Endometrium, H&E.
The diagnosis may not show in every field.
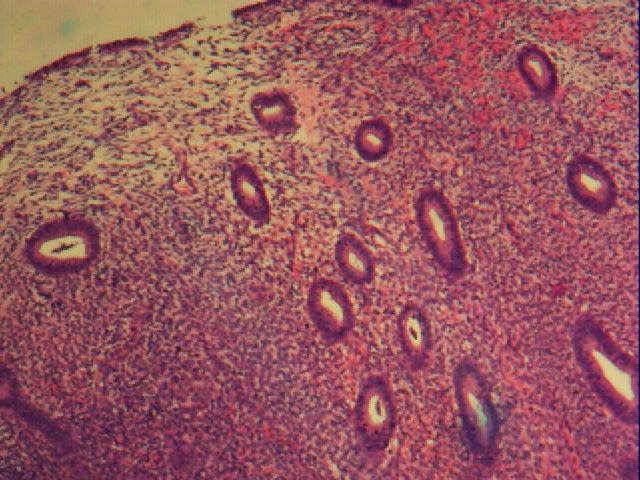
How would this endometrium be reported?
Proliferative-phase endometrium.